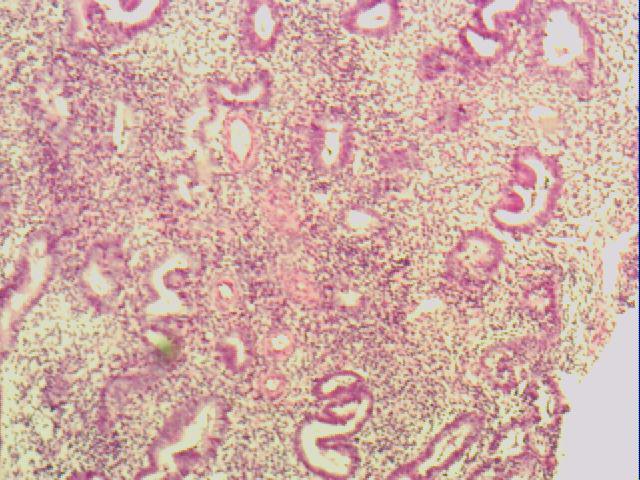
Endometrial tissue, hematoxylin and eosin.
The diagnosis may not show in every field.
Diagnosis: normal endometrium, proliferative (follicular) phase.